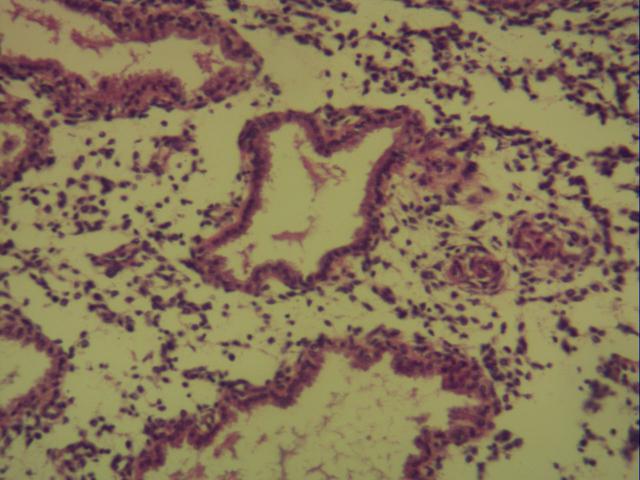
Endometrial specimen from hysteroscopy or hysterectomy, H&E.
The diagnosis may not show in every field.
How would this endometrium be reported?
Normal secretory endometrium.